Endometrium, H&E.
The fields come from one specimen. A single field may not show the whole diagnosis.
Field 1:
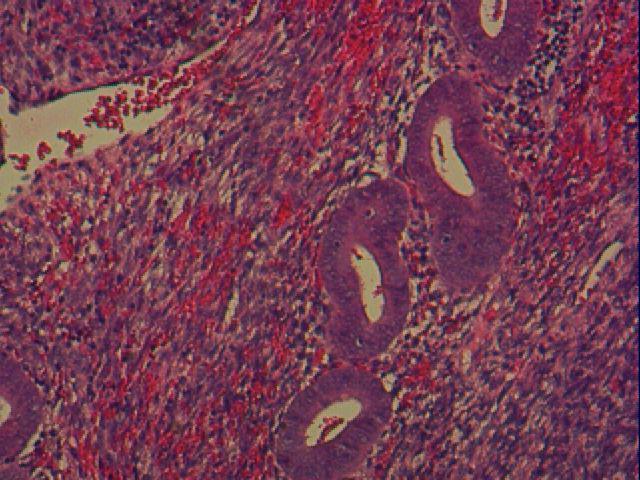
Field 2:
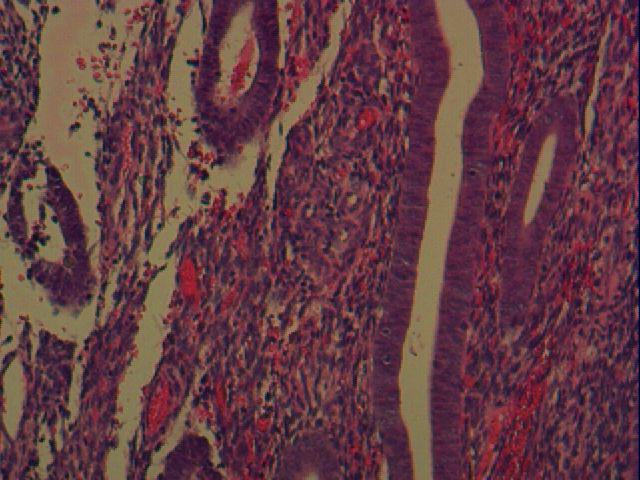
Impression: proliferative-phase endometrium.